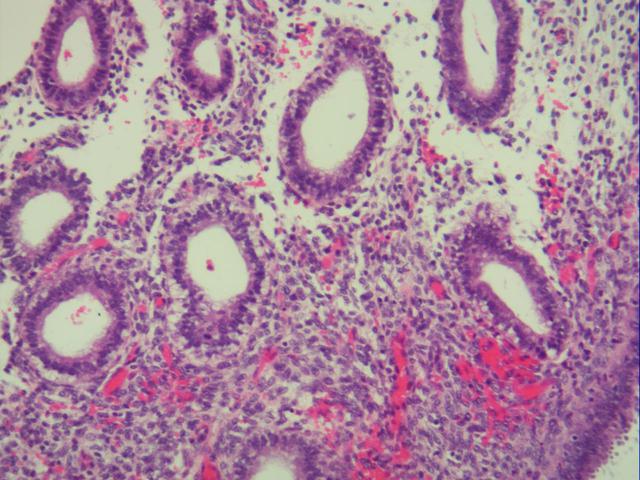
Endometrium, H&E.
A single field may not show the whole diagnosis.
Diagnosis: normal secretory endometrium.